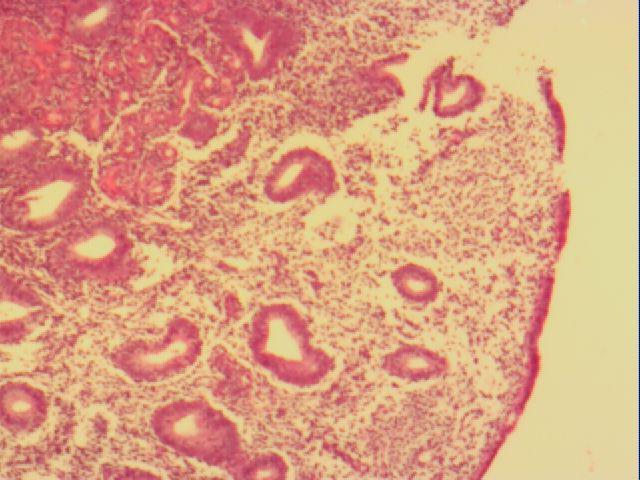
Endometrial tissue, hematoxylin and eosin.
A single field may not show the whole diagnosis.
Impression: benign endometrial polyp.